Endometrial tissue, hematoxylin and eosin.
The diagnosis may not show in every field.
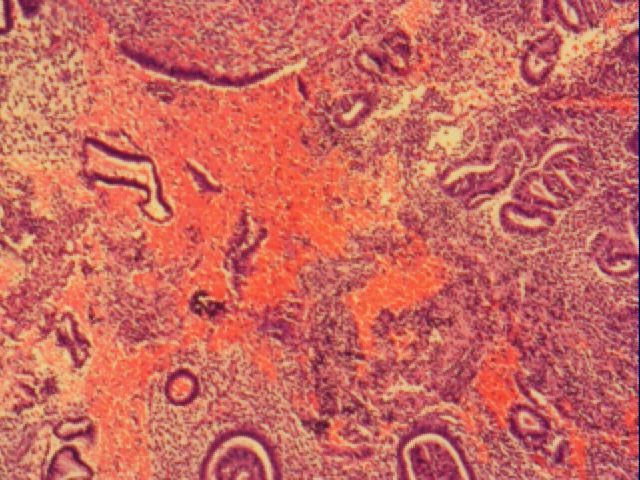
The findings are those of a benign endometrial polyp.